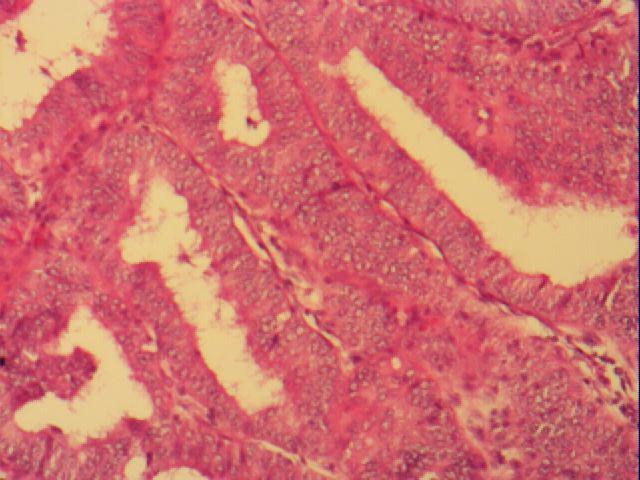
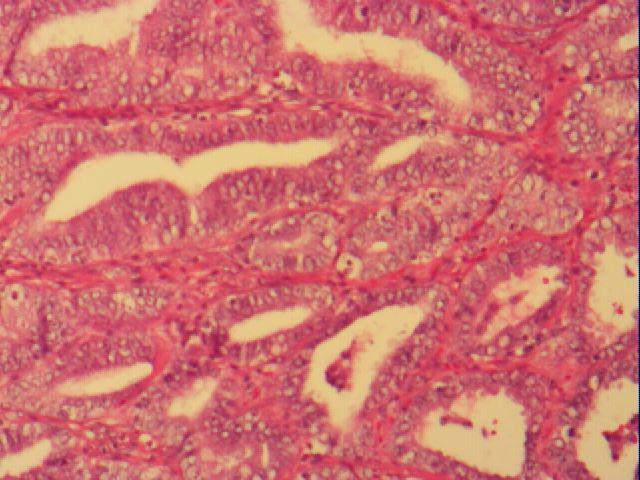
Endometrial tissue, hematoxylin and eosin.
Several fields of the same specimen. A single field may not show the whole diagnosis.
The findings are those of adenocarcinoma of the endometrium.